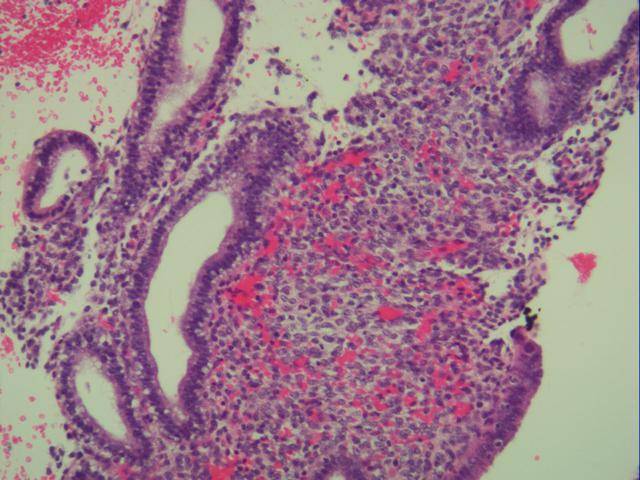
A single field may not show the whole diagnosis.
H&E section of the uterine lining.
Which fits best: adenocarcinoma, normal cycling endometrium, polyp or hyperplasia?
Normal cycling endometrium.
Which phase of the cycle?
Secretory.